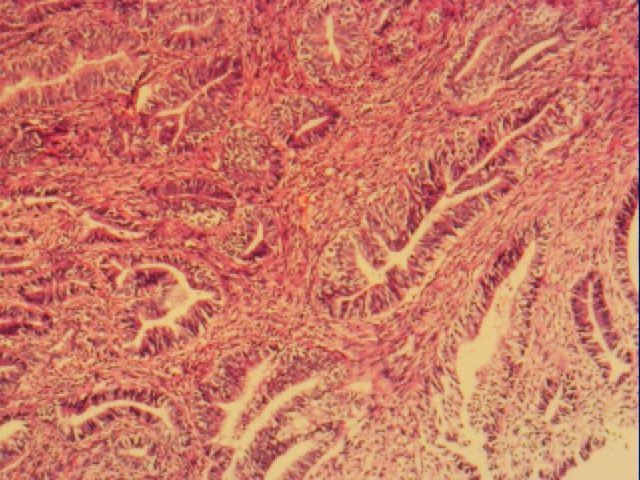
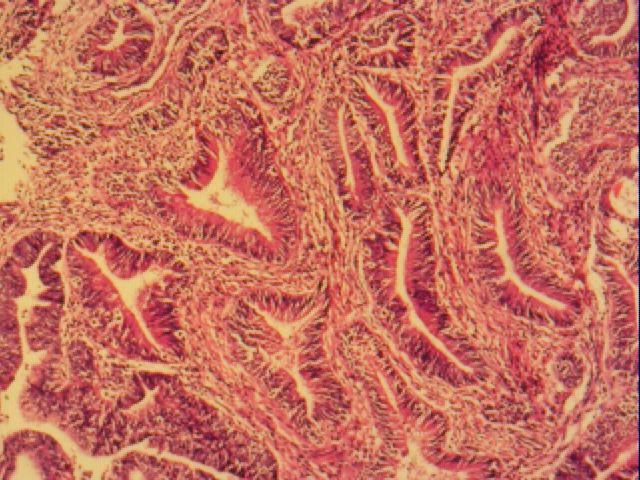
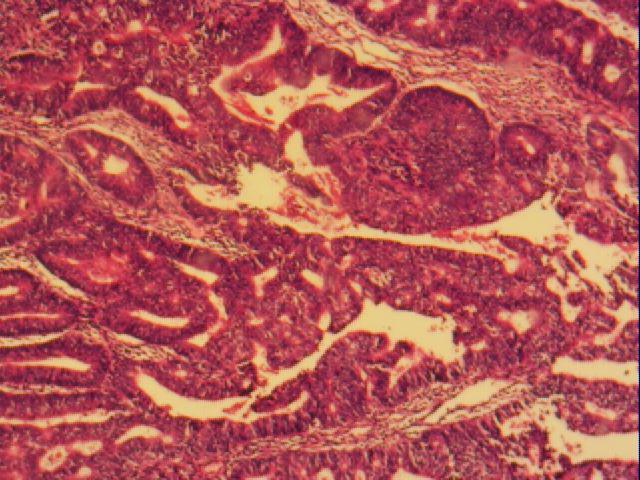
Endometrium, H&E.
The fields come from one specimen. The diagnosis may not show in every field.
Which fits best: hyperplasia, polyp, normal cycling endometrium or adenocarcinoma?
Adenocarcinoma.